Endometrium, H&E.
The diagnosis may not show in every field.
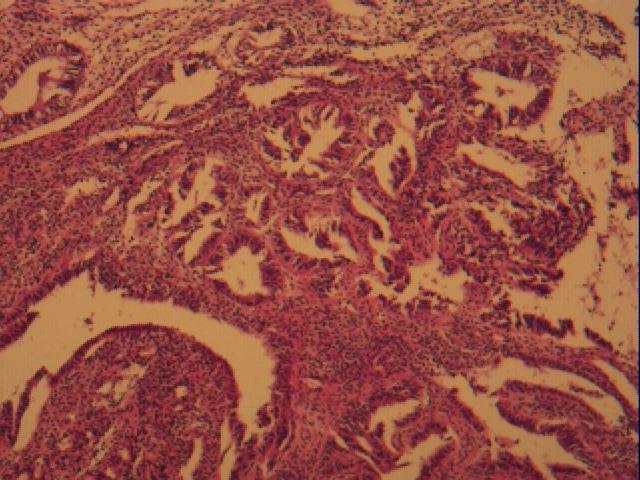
Diagnosis: endometrial hyperplasia, complex pattern.